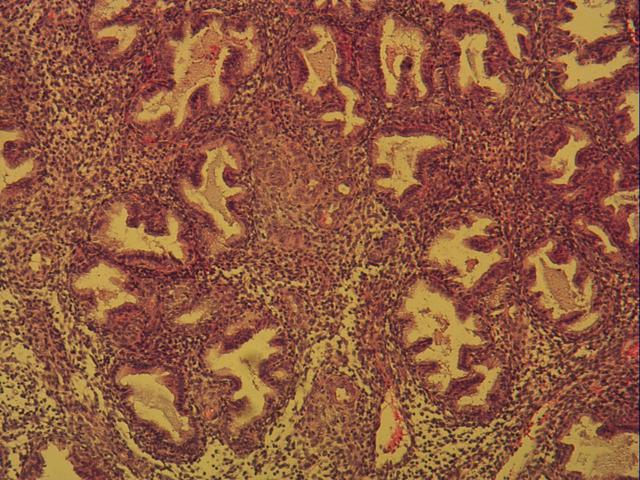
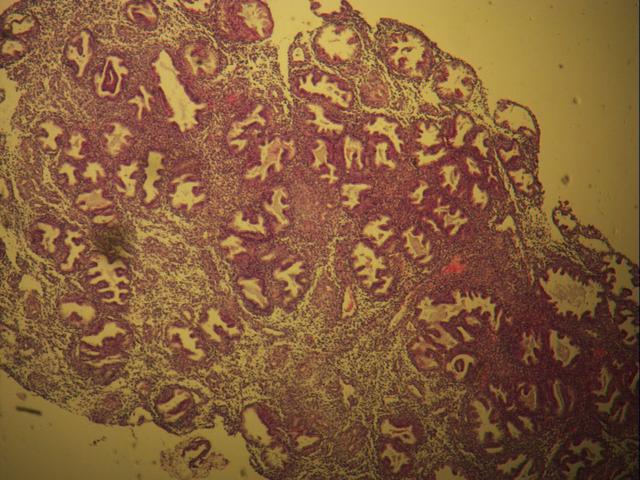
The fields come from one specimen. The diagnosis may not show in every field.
Endometrial tissue, hematoxylin and eosin.
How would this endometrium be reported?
Secretory-phase endometrium.